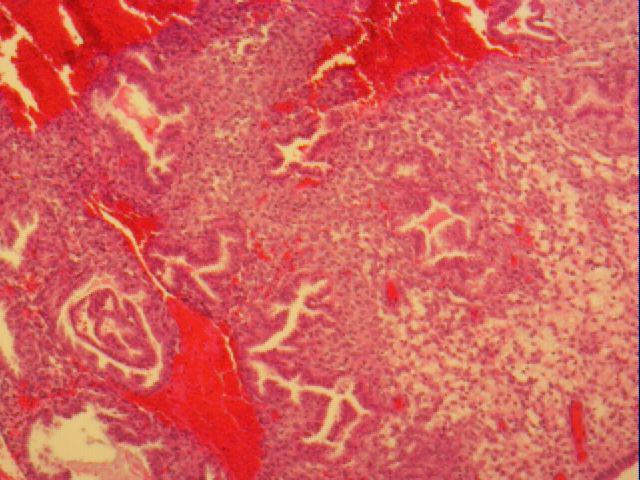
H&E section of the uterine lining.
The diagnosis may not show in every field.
Impression: normal secretory endometrium.